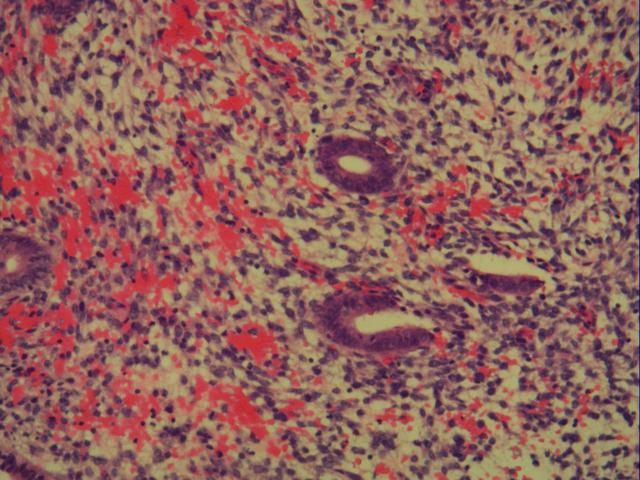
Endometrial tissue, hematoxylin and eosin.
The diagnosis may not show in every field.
The findings are those of normal proliferative endometrium.